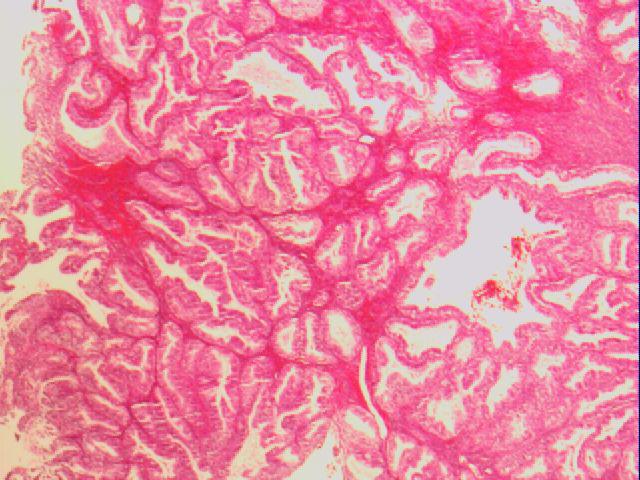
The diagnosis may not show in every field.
Endometrial specimen from hysteroscopy or hysterectomy, H&E.
The tissue shows complex endometrial hyperplasia.